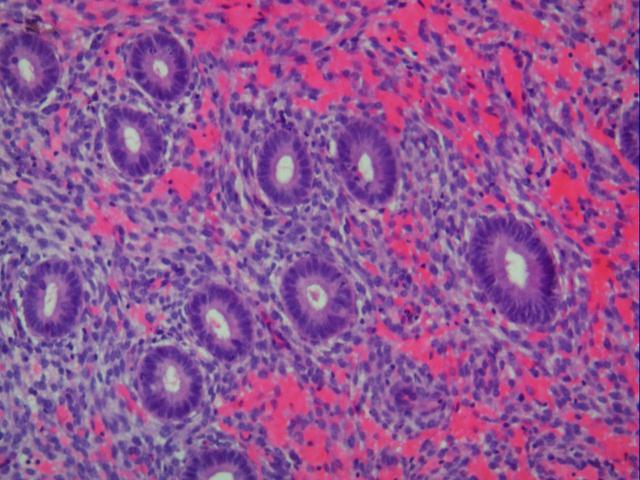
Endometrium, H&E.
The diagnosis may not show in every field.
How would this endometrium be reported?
Proliferative-phase endometrium.